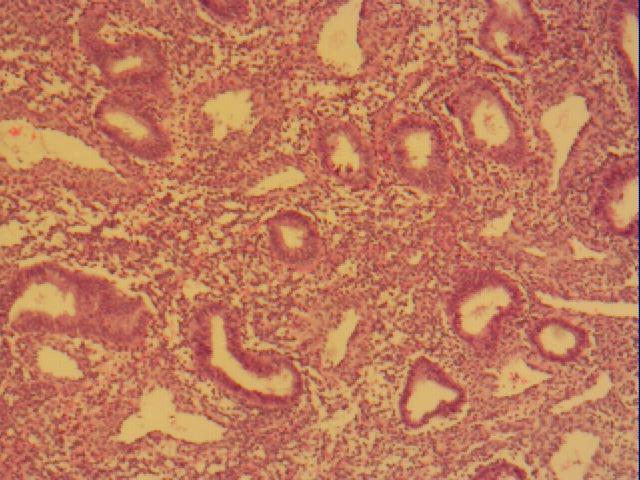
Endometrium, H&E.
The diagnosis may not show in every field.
Diagnosis: endometrial polyp.